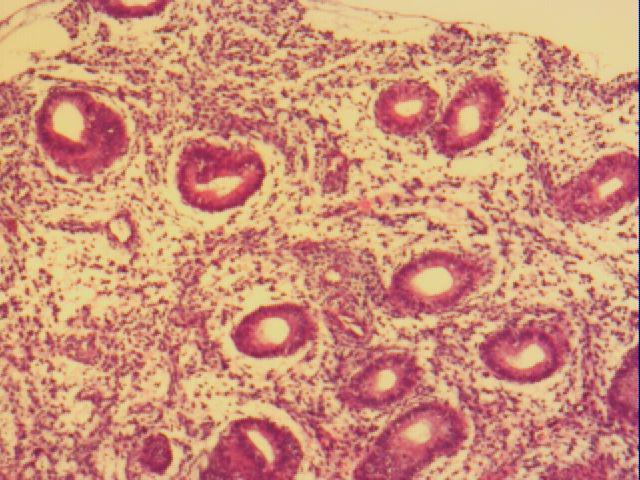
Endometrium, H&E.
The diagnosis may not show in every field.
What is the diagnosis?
Endometrial polyp.